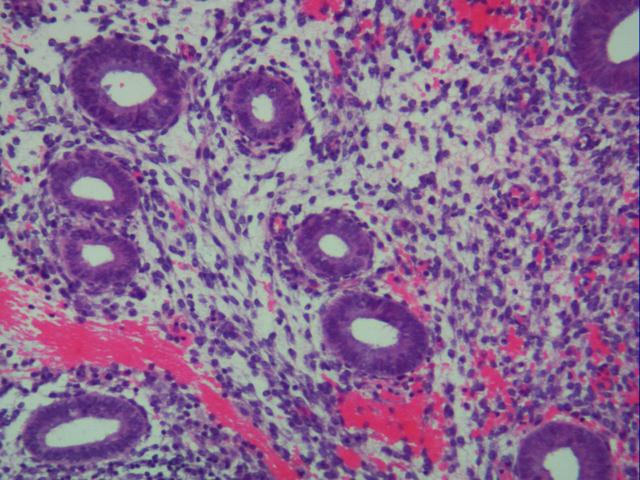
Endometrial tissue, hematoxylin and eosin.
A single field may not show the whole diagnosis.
The findings are those of normal endometrium, proliferative (follicular) phase.